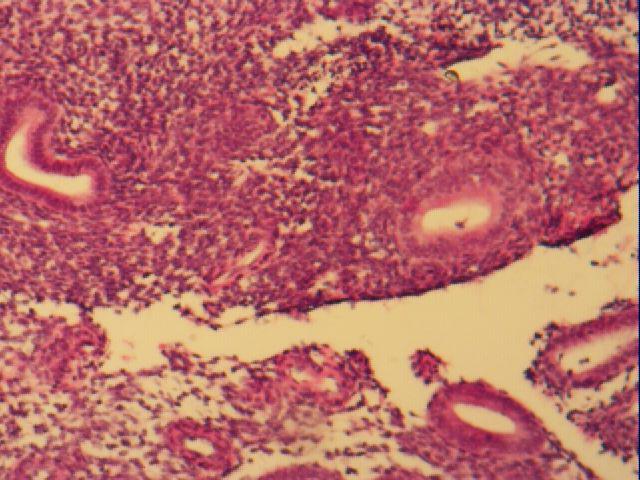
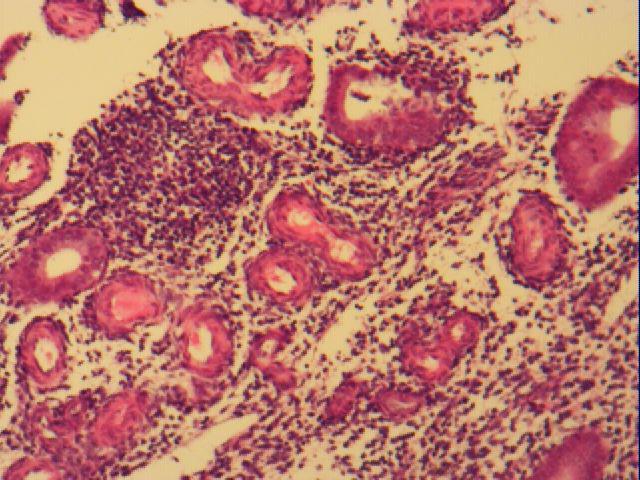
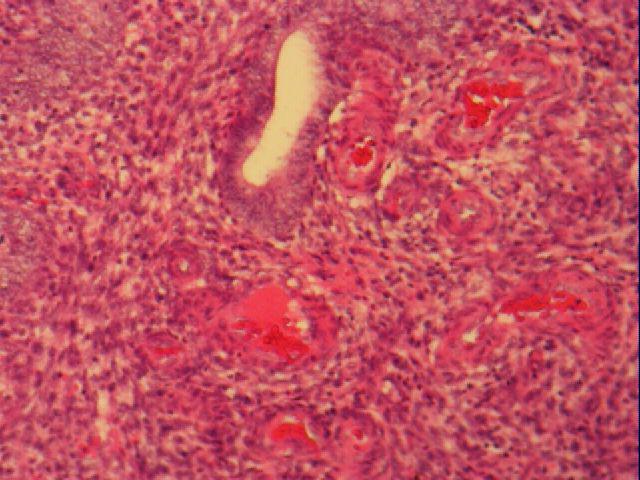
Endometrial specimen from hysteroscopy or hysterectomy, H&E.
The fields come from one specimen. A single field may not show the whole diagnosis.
The findings are those of a benign endometrial polyp.